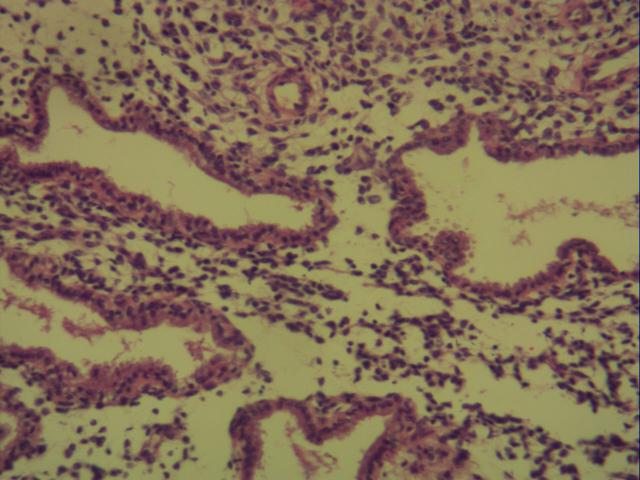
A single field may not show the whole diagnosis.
H&E section of the uterine lining.
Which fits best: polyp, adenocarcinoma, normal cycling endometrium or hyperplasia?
Normal cycling endometrium.
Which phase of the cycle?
Secretory.